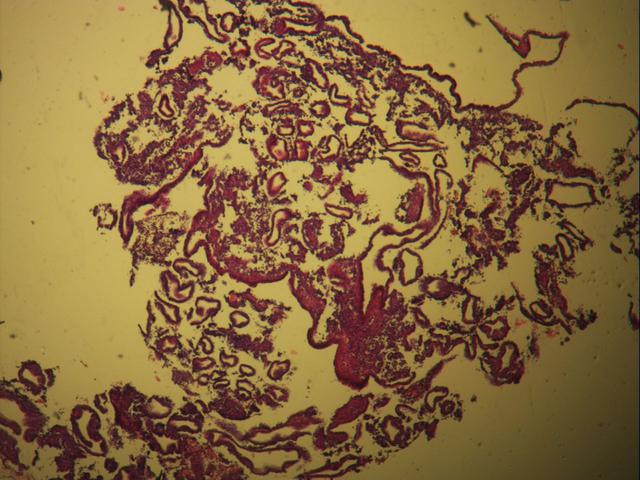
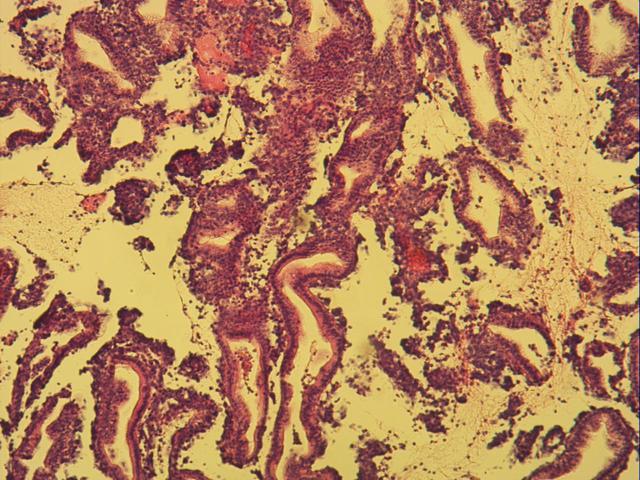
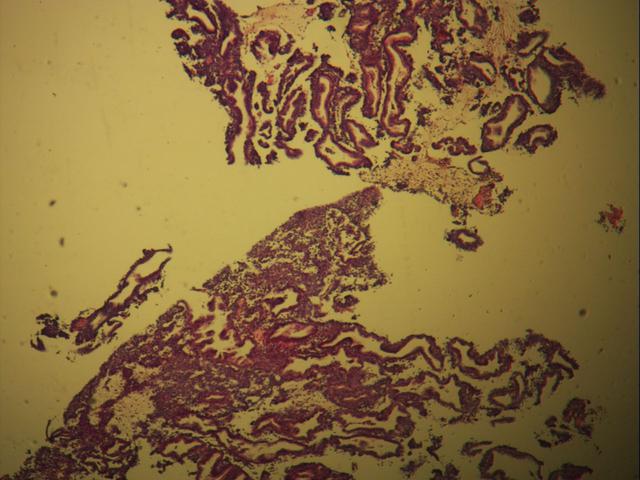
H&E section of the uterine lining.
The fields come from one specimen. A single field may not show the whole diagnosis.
Impression: normal endometrium, menstrual phase.